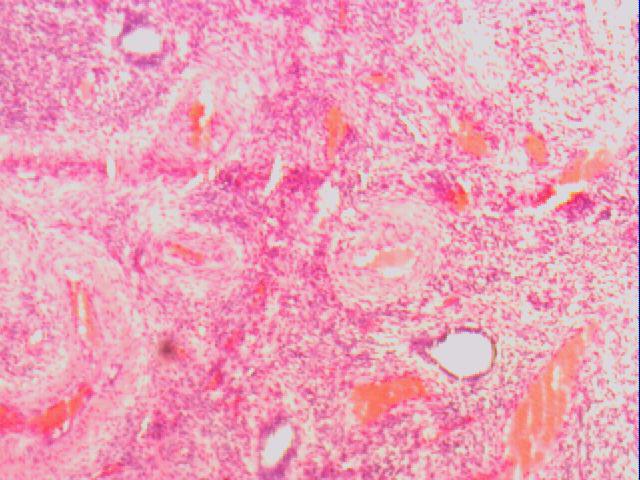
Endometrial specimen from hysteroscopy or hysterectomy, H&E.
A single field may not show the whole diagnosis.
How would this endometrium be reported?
Endometrial polyp.